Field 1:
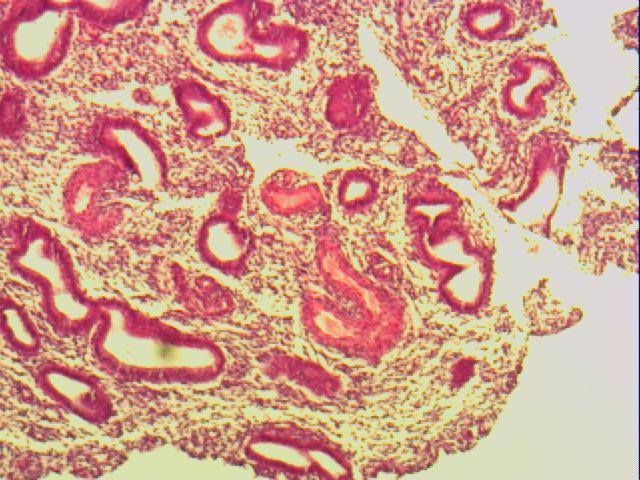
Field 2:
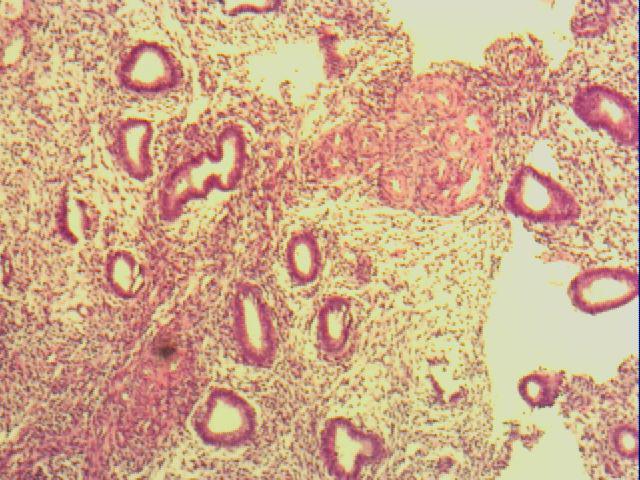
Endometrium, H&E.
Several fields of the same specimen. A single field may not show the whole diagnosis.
The tissue shows normal endometrium, proliferative (follicular) phase.